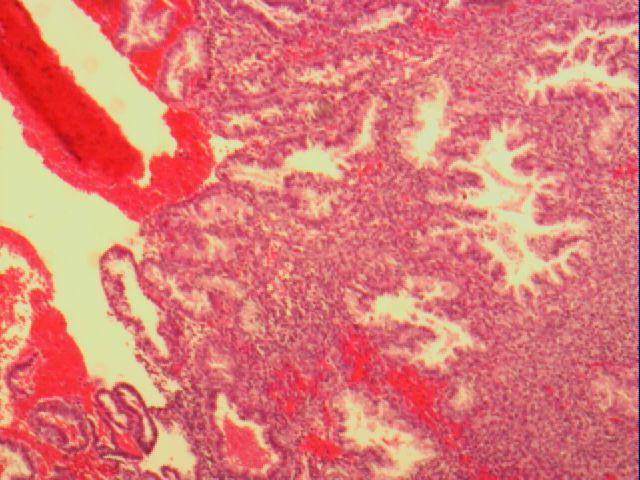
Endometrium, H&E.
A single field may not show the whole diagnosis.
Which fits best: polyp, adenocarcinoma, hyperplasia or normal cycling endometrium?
Normal cycling endometrium.
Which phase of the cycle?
Secretory.